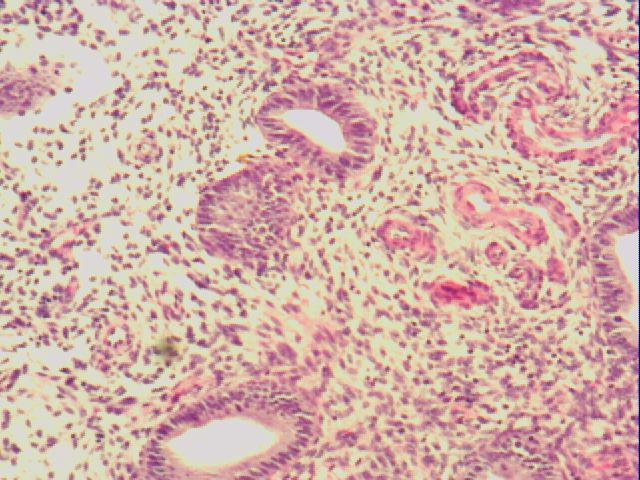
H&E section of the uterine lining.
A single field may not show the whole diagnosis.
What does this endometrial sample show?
Endometrial polyp.